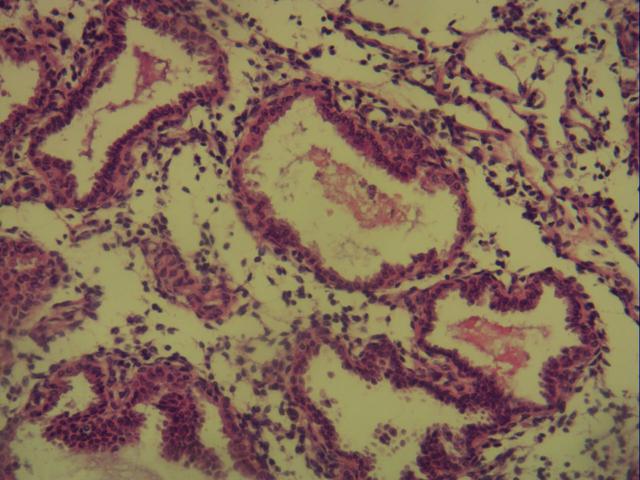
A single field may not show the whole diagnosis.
Endometrium, H&E.
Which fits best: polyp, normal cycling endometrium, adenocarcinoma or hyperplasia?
Normal cycling endometrium.
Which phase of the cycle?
Secretory.